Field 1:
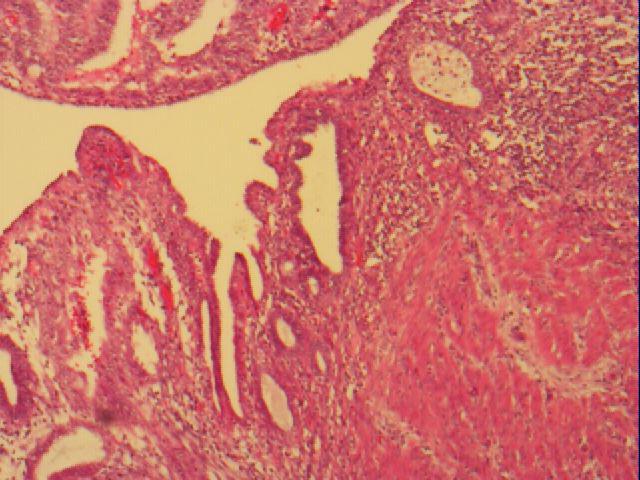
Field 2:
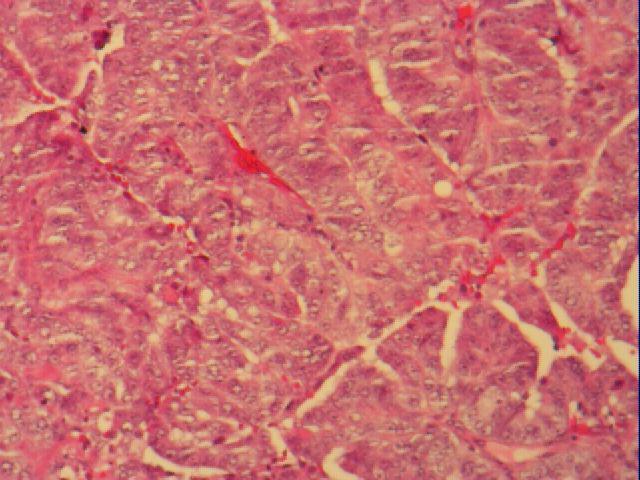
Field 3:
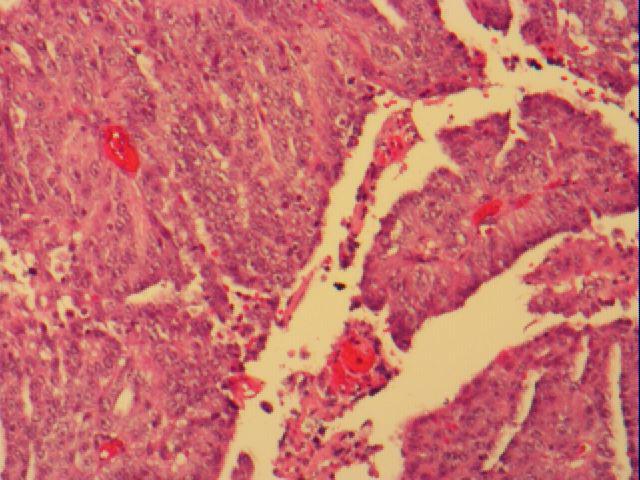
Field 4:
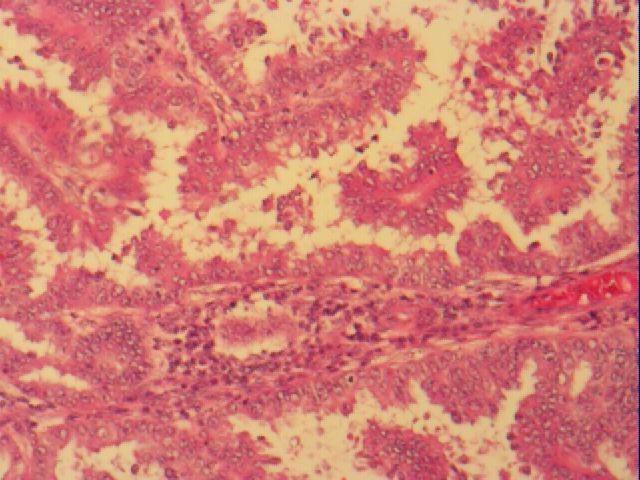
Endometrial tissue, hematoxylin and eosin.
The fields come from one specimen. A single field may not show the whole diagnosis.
The tissue shows adenocarcinoma of the endometrium.